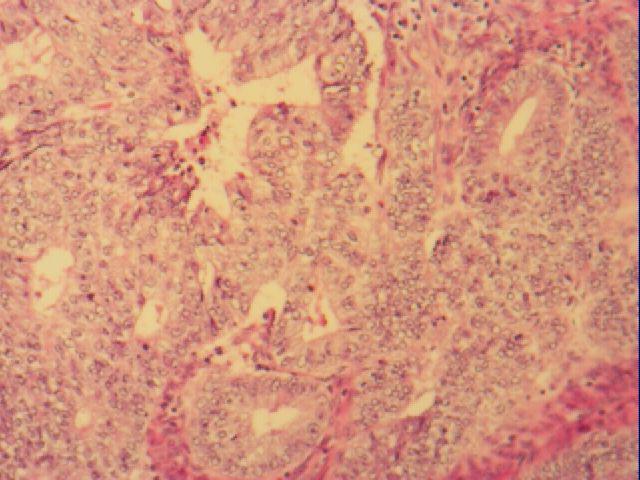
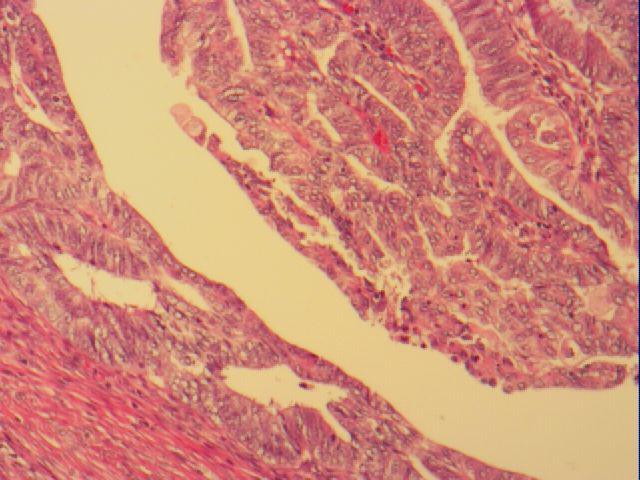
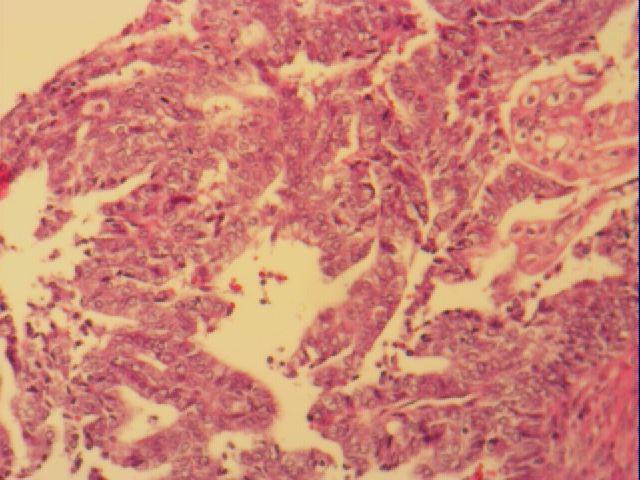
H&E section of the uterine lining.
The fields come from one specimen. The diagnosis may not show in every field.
Diagnosis: adenocarcinoma of the endometrium.